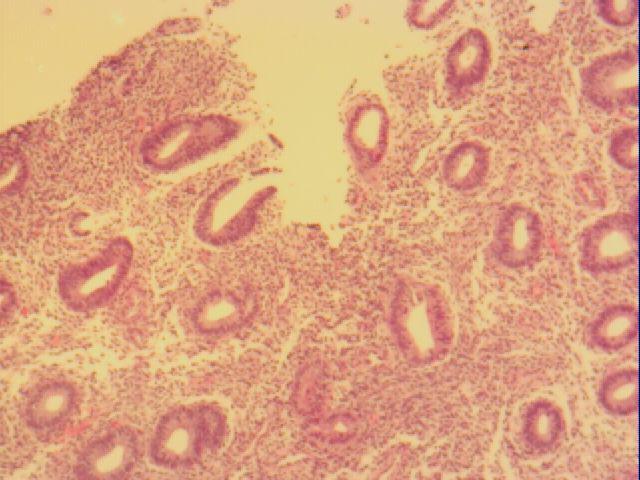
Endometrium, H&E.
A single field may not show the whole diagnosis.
The findings are those of normal endometrium, proliferative (follicular) phase.